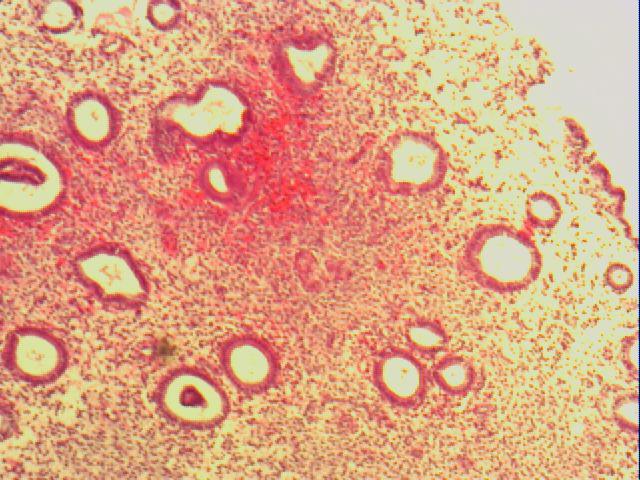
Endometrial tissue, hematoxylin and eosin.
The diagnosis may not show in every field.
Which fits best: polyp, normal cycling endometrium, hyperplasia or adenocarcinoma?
Normal cycling endometrium.
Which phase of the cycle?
Proliferative.